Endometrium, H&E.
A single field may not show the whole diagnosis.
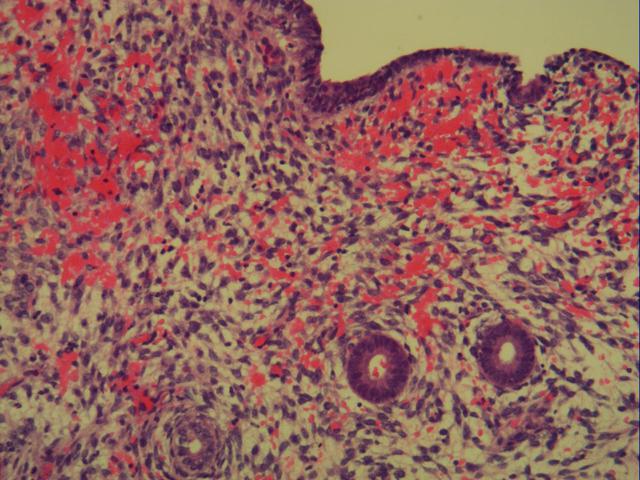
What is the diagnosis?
Proliferative-phase endometrium.